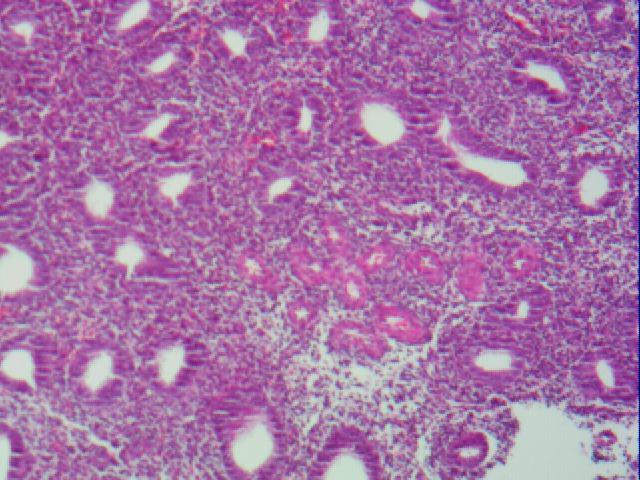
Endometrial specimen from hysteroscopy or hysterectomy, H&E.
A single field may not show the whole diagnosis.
Impression: endometrial polyp.